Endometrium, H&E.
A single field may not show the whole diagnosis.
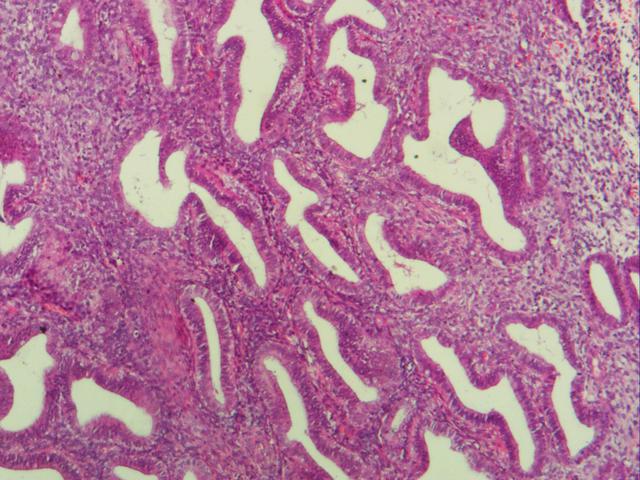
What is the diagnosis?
Simple endometrial hyperplasia without atypia.